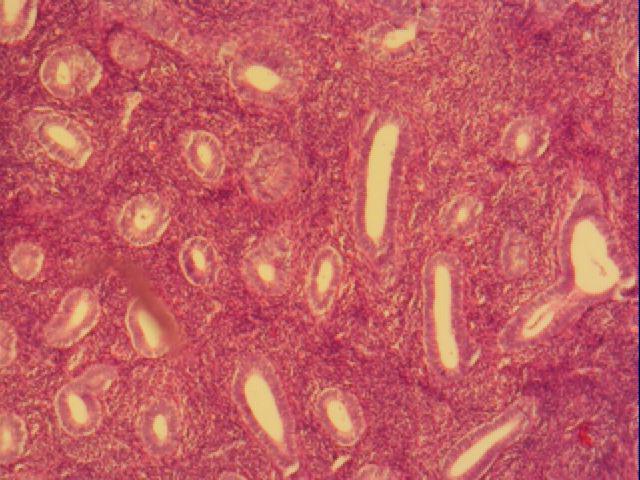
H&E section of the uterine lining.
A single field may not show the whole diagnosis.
The tissue shows adenocarcinoma of the endometrium.